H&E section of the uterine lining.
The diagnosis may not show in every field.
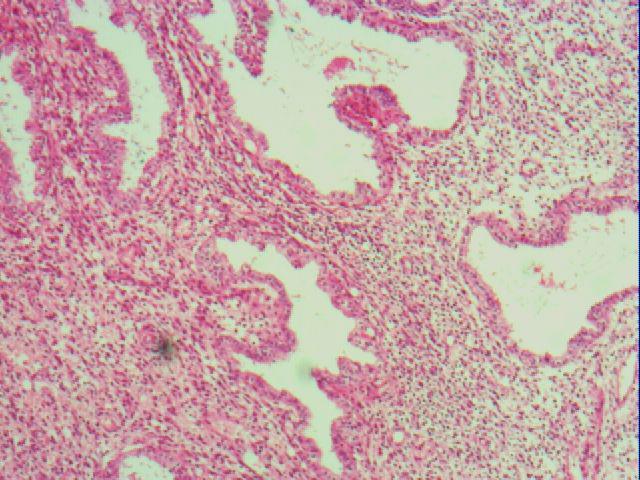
Impression: secretory-phase endometrium.